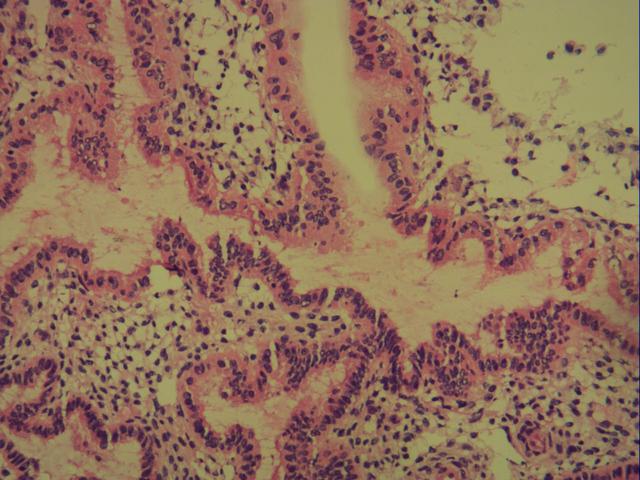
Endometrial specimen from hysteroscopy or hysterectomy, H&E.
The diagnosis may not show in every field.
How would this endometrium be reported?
Secretory-phase endometrium.